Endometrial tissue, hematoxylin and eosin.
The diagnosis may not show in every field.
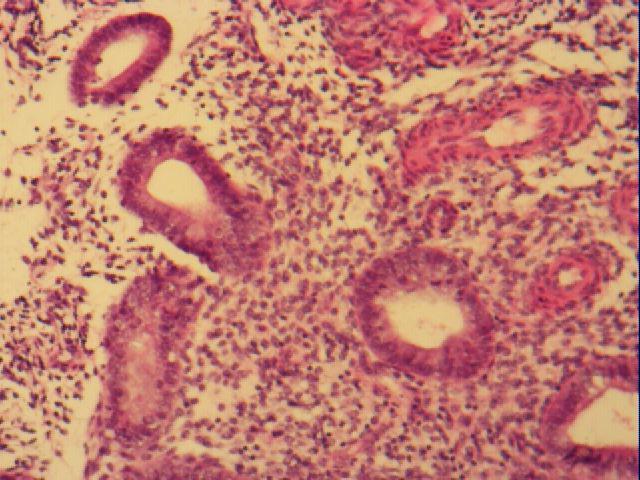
The tissue shows a benign endometrial polyp.